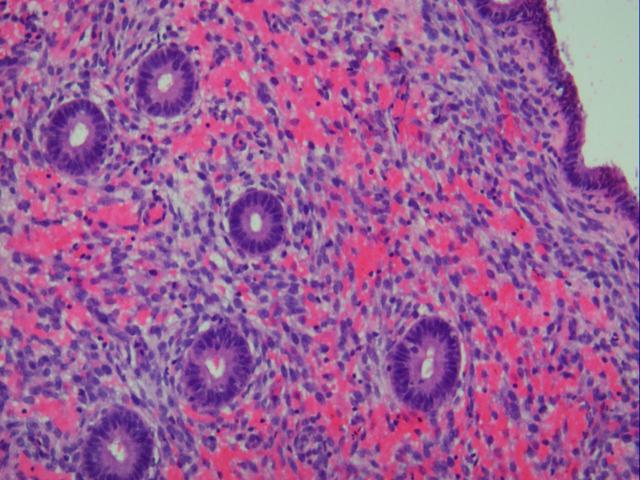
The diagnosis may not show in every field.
Endometrial specimen from hysteroscopy or hysterectomy, H&E.
Diagnosis: normal proliferative endometrium.